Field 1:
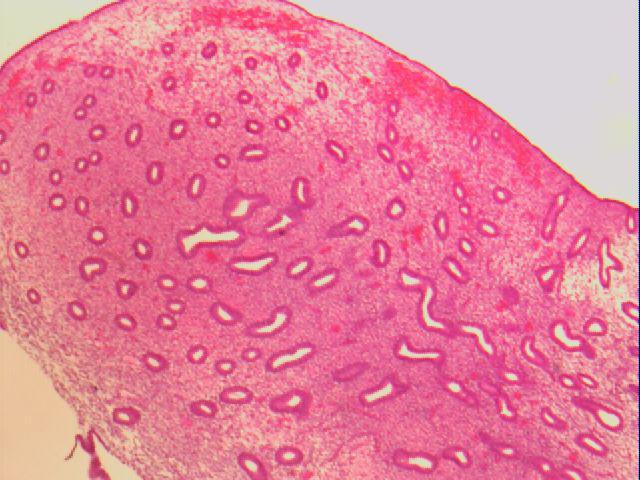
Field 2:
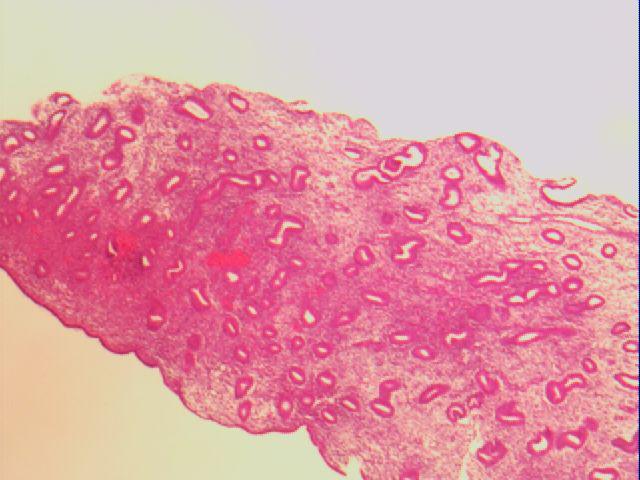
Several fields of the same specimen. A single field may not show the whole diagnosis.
H&E section of the uterine lining.
The tissue shows normal endometrium, proliferative (follicular) phase.